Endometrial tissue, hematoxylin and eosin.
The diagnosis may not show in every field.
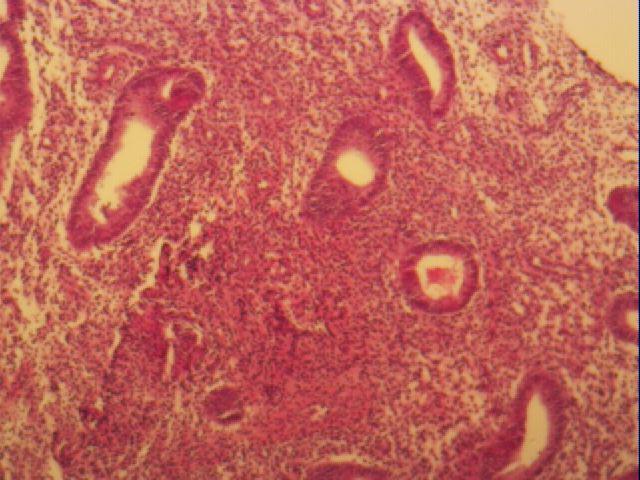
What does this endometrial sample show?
Normal endometrium, proliferative (follicular) phase.